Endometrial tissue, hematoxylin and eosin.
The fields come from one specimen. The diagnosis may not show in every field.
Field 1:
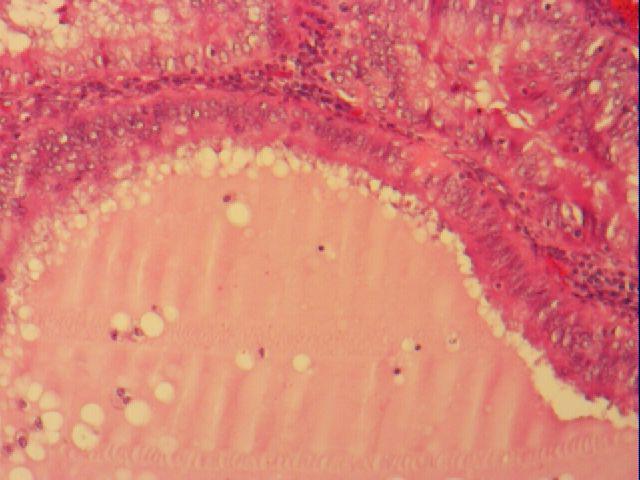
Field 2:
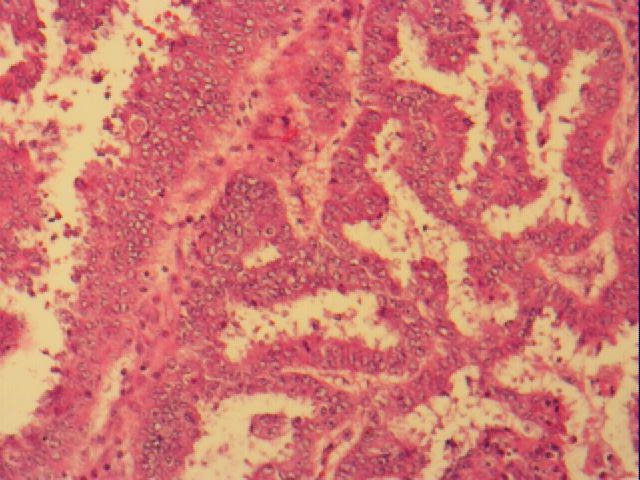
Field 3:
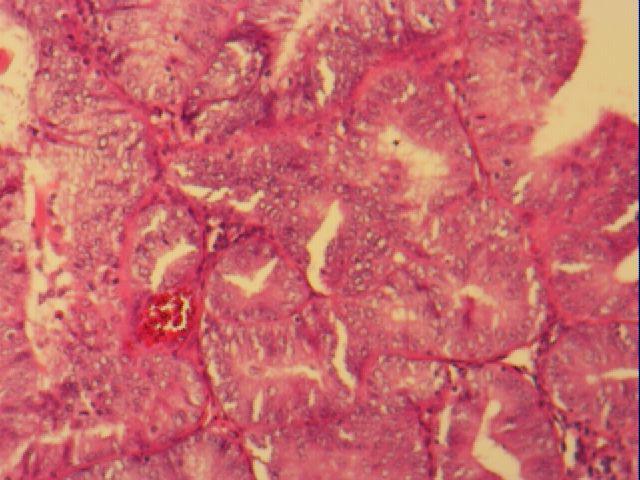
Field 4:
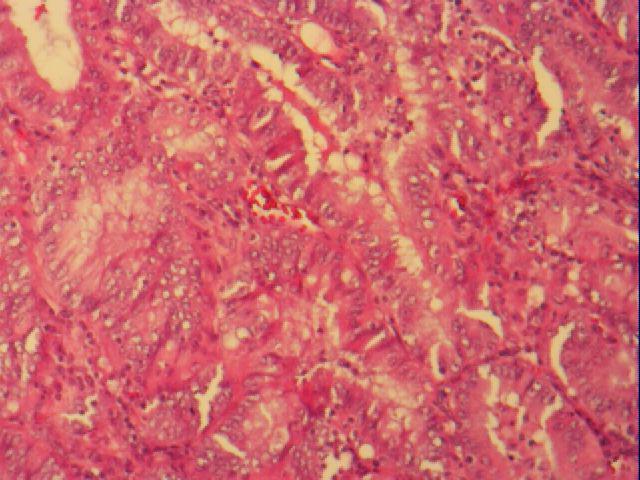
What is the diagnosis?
Adenocarcinoma of the endometrium.